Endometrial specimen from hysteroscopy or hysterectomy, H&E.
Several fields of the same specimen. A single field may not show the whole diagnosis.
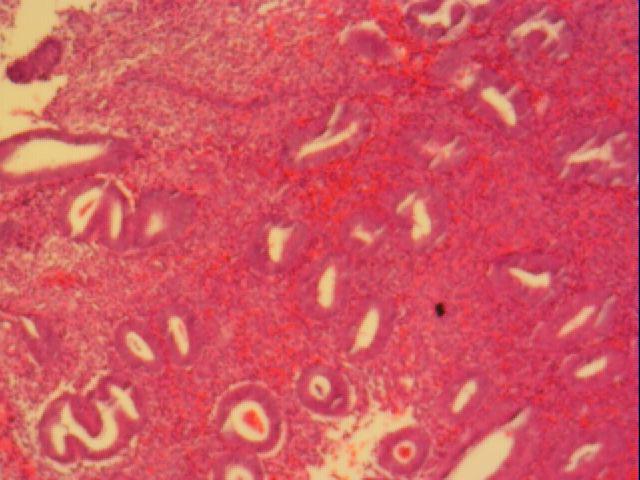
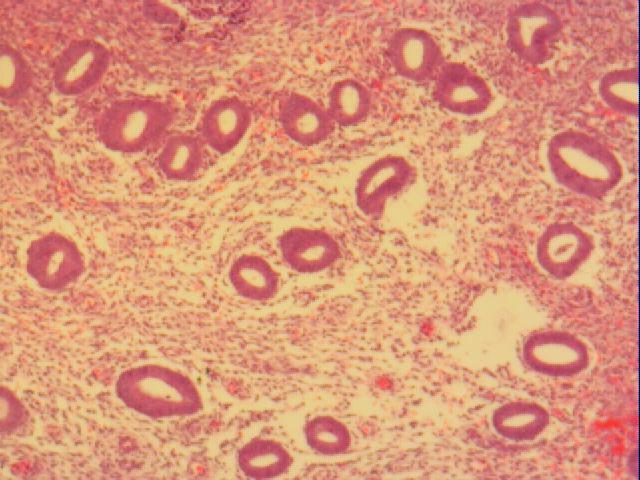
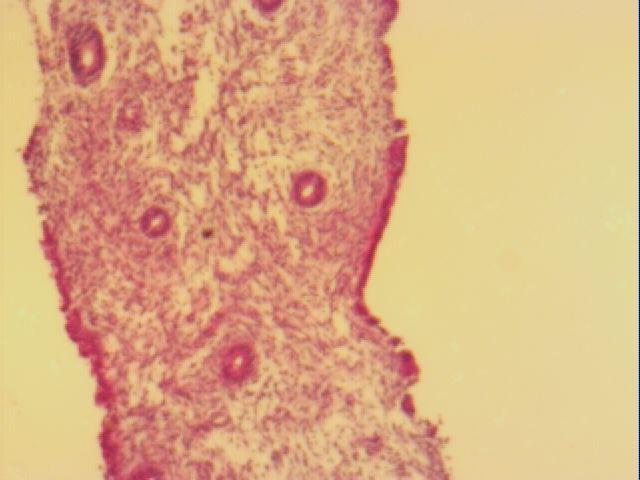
Impression: normal proliferative endometrium.